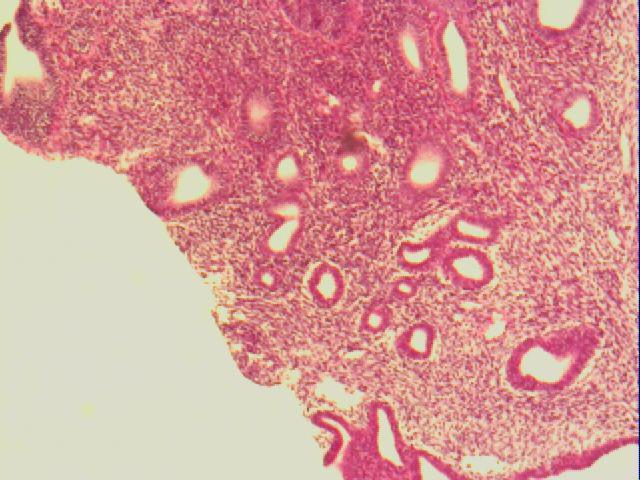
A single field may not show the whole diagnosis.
Endometrial tissue, hematoxylin and eosin.
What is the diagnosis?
Normal proliferative endometrium.